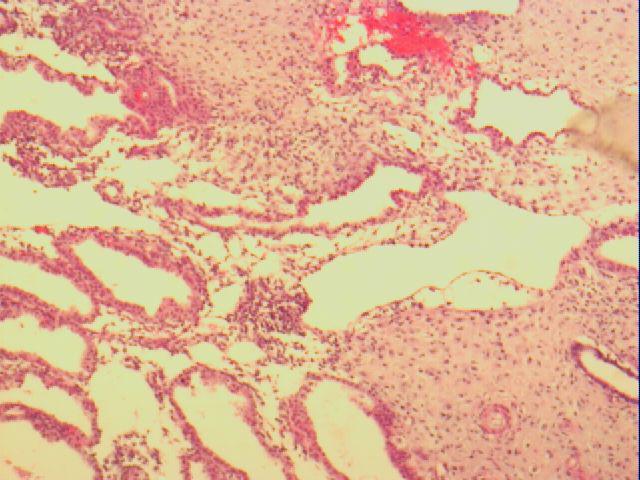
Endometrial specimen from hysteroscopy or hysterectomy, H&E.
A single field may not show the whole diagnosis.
Impression: normal secretory endometrium.